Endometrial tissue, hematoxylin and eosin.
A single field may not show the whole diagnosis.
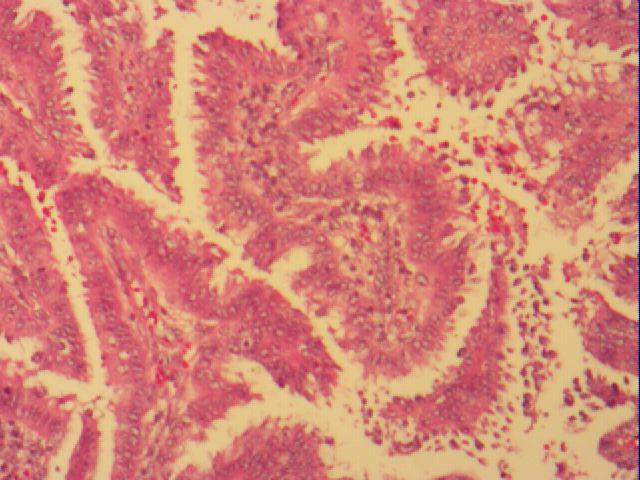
The findings are those of adenocarcinoma of the endometrium.